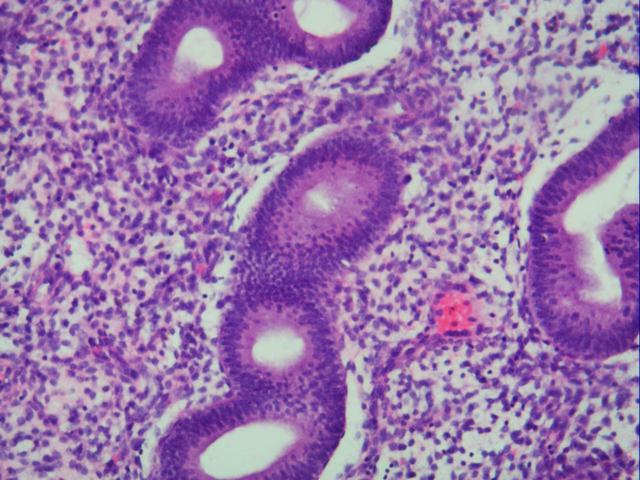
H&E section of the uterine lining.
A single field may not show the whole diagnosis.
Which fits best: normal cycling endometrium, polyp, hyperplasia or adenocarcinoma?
Normal cycling endometrium.
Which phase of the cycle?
Proliferative.